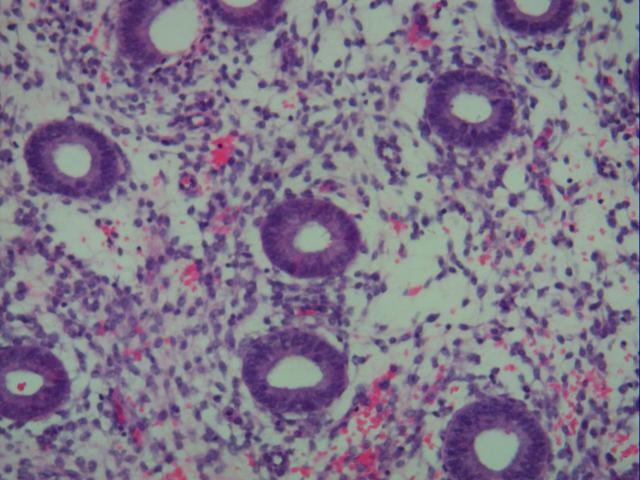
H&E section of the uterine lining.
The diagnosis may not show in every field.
Diagnosis: normal endometrium, proliferative (follicular) phase.